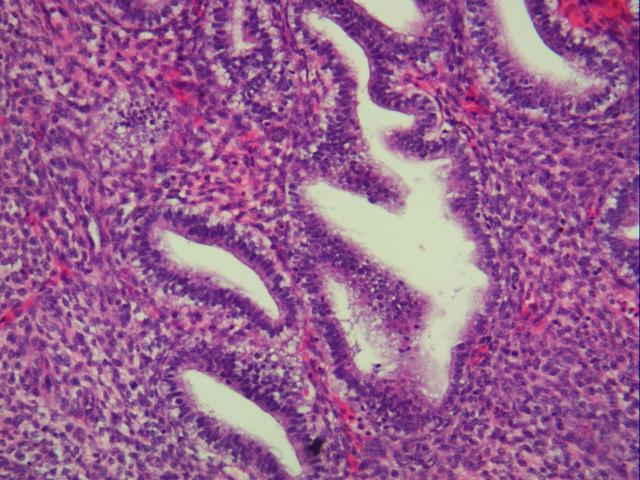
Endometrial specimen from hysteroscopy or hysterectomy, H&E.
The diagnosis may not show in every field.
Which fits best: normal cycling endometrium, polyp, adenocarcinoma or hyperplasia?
Normal cycling endometrium.
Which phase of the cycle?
Secretory.